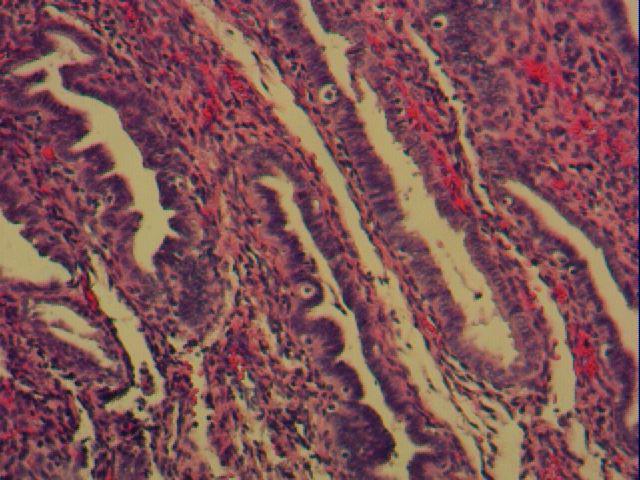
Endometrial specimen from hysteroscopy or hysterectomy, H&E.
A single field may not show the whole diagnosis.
Impression: normal endometrium, secretory (luteal) phase.